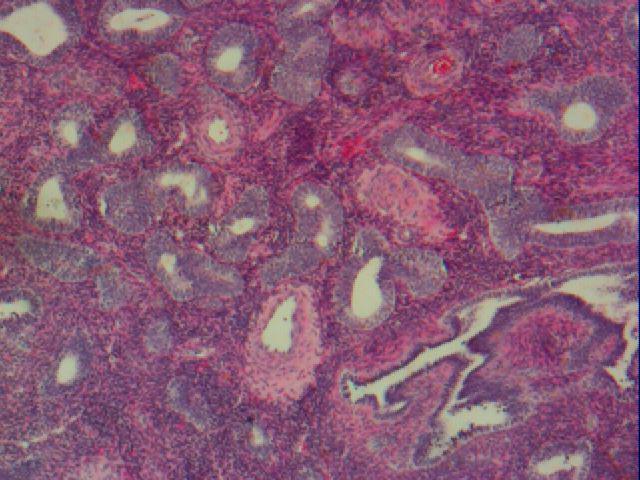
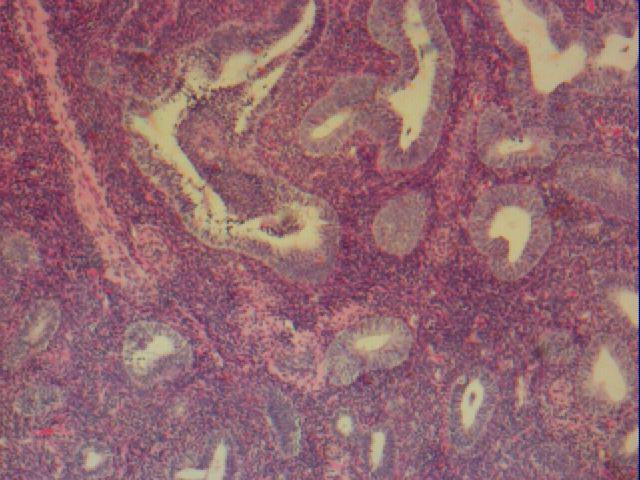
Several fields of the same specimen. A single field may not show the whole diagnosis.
H&E section of the uterine lining.
The tissue shows endometrial hyperplasia, complex pattern.